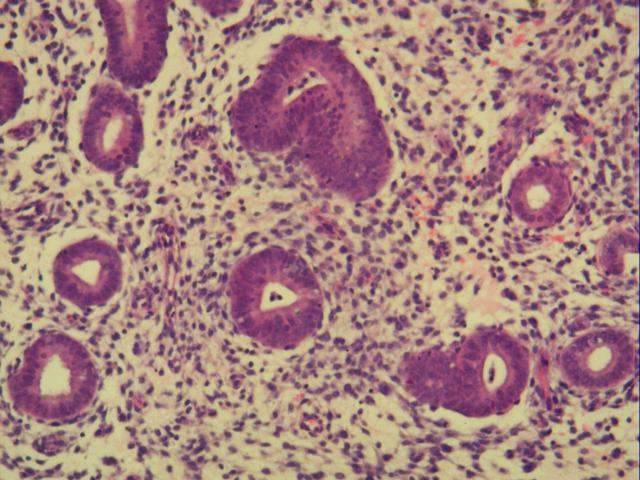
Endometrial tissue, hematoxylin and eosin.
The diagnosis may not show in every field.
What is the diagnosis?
Normal proliferative endometrium.